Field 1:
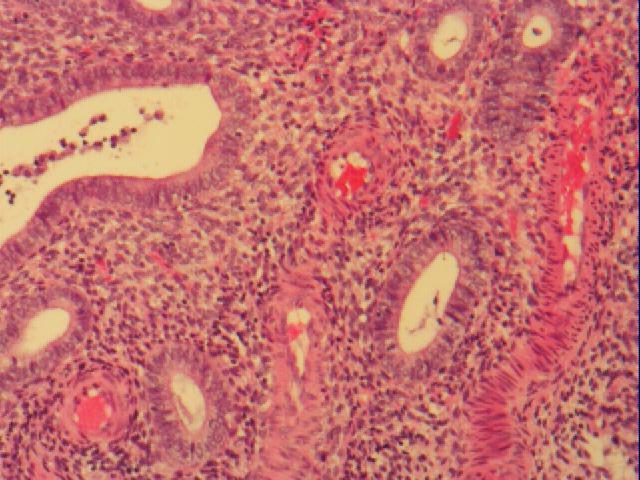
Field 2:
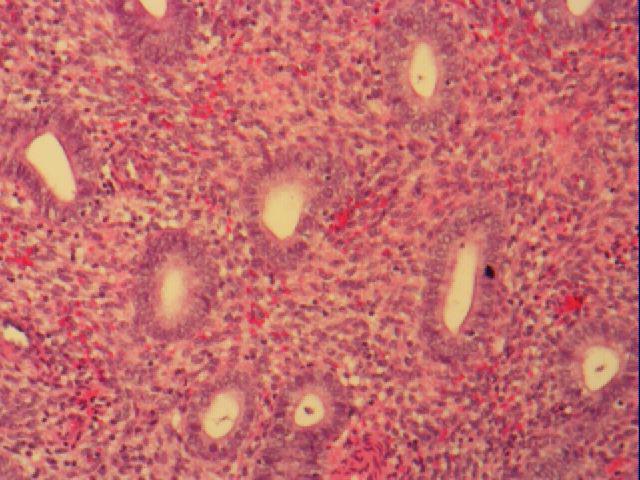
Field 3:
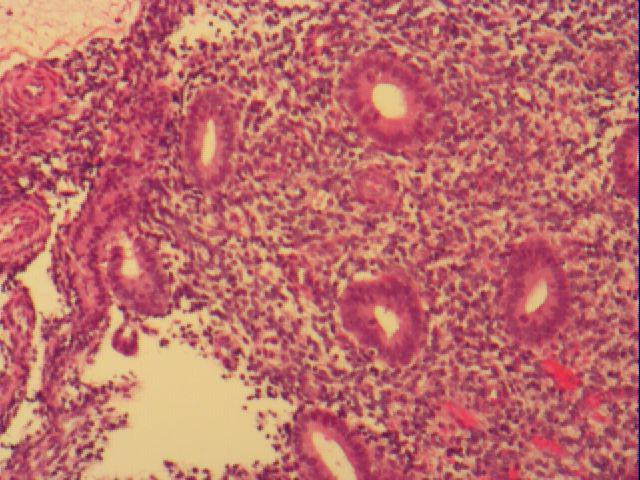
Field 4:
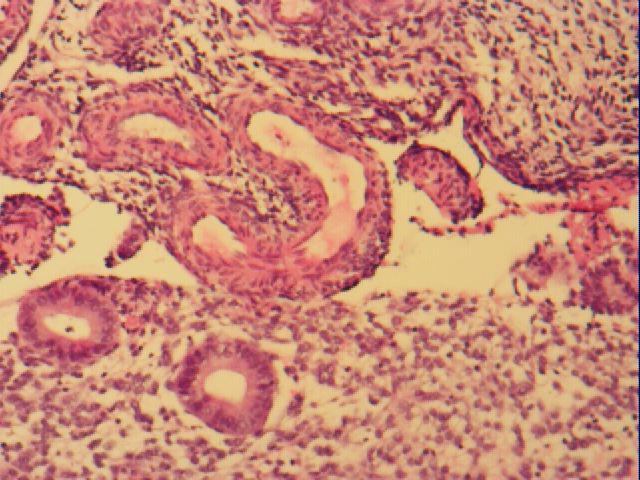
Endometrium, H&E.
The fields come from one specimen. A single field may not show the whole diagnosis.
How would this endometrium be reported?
Benign endometrial polyp.